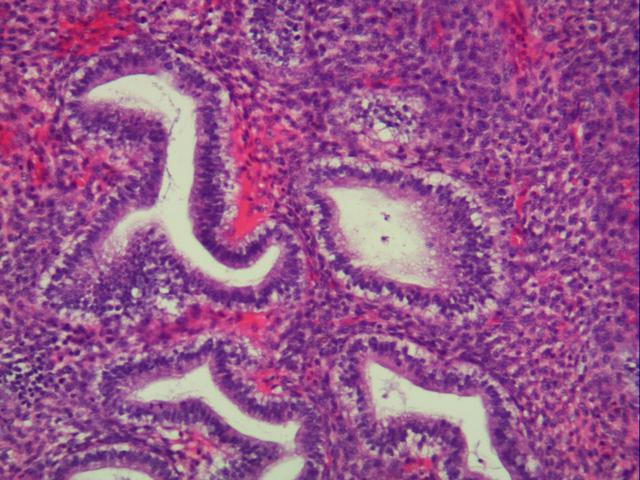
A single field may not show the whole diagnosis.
Endometrial specimen from hysteroscopy or hysterectomy, H&E.
The tissue shows secretory-phase endometrium.